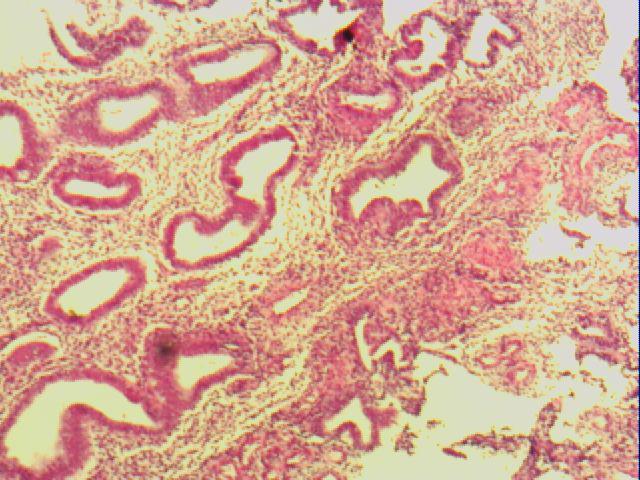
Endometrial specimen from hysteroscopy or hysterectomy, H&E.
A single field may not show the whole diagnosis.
The findings are those of proliferative-phase endometrium.